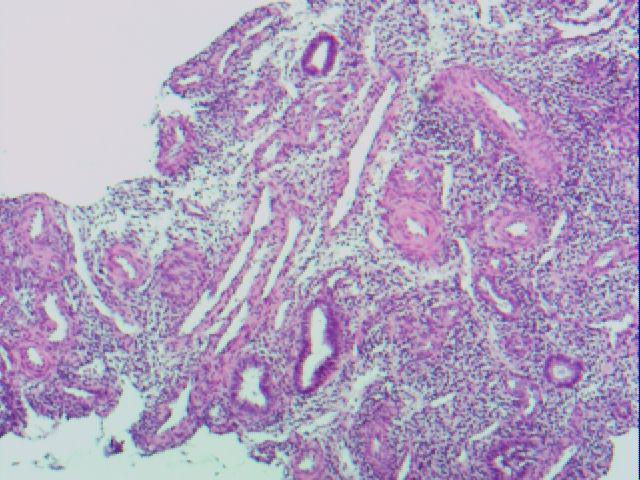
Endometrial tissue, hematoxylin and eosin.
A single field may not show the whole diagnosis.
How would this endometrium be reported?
Benign endometrial polyp.